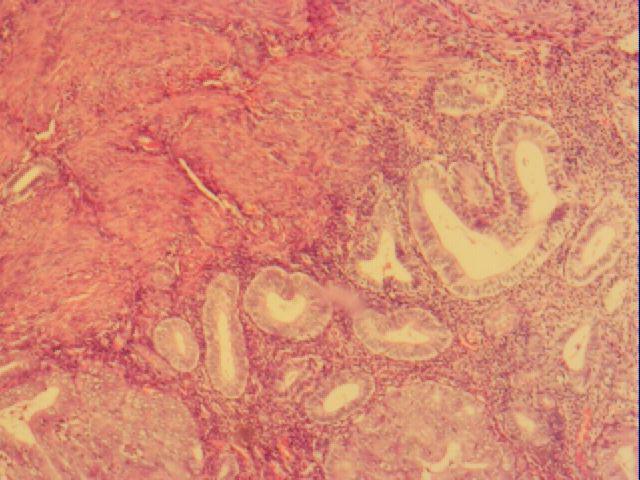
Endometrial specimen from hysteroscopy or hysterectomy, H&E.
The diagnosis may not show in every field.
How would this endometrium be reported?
Endometrial adenocarcinoma.